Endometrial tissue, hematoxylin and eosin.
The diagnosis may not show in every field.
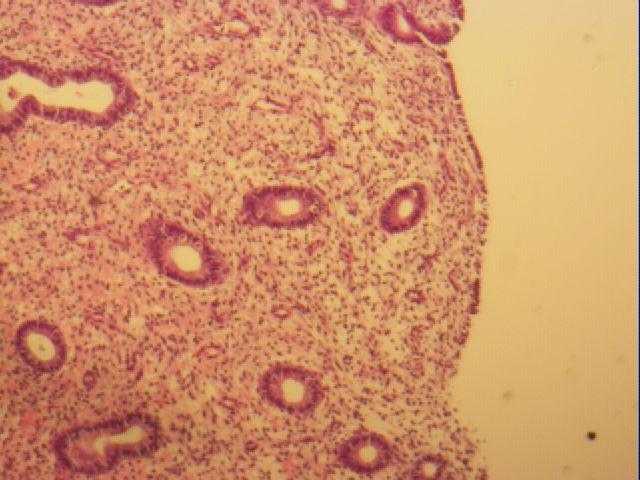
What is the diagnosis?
Proliferative-phase endometrium.